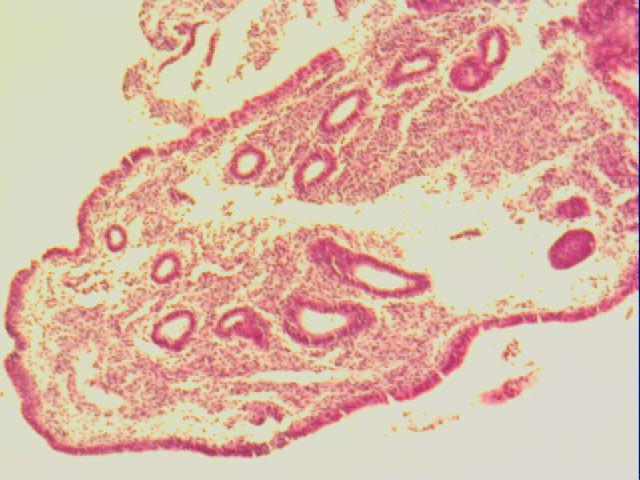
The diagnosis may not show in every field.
H&E section of the uterine lining.
Impression: proliferative-phase endometrium.